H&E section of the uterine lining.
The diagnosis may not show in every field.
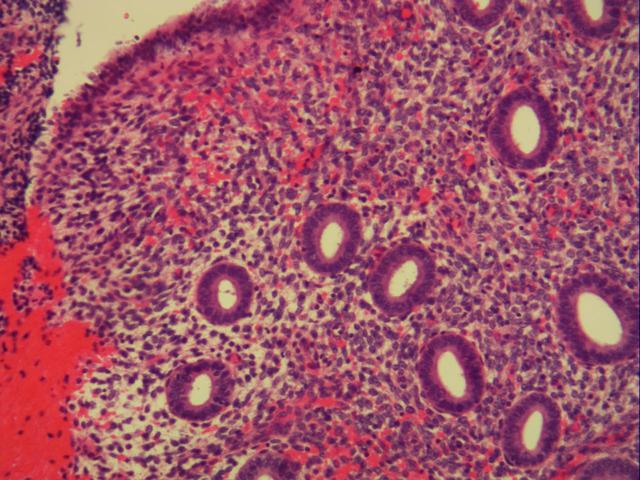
Diagnosis: normal proliferative endometrium.